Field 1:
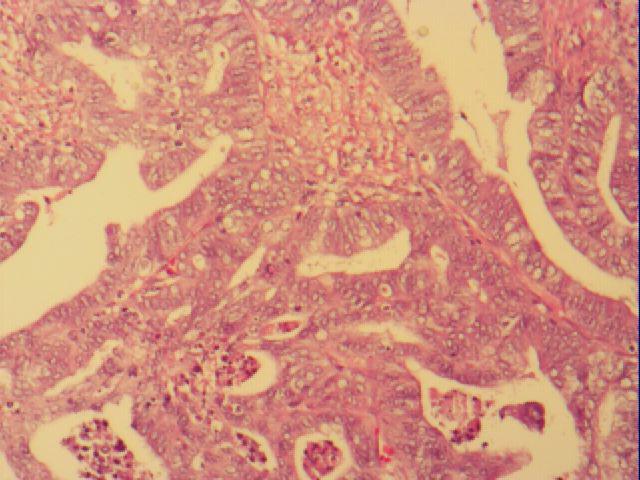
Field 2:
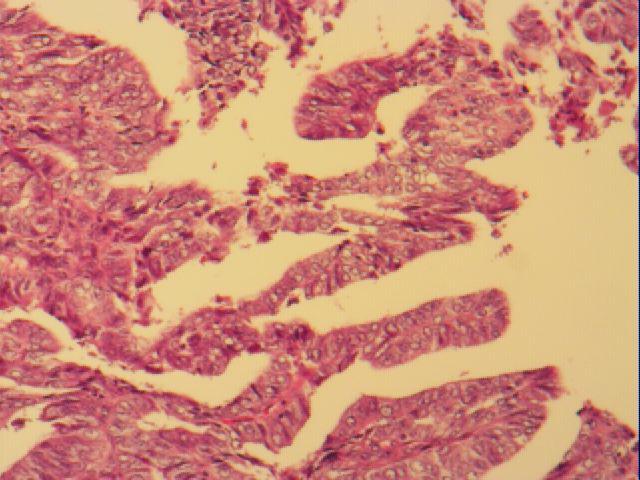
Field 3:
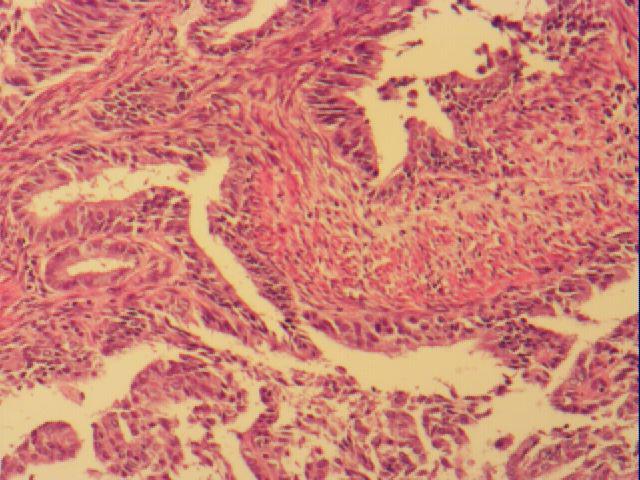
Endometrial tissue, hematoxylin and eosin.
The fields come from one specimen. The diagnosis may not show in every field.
Diagnosis: endometrial adenocarcinoma.